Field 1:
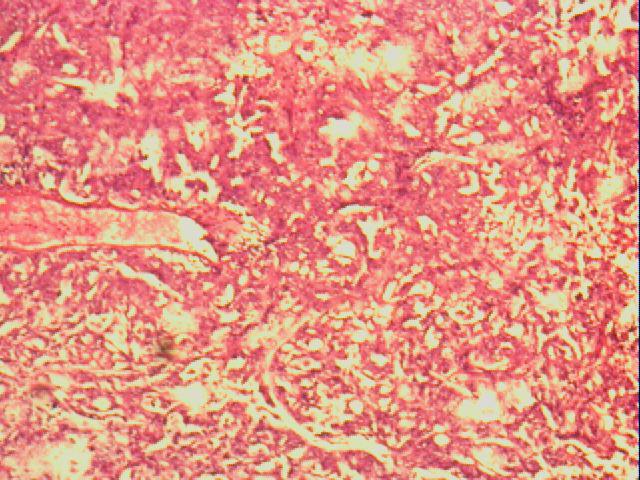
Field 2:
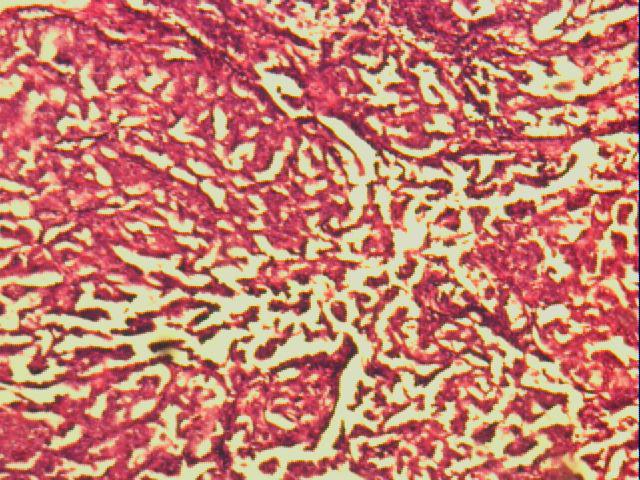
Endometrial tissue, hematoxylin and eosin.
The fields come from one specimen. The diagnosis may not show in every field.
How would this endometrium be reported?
Adenocarcinoma of the endometrium.